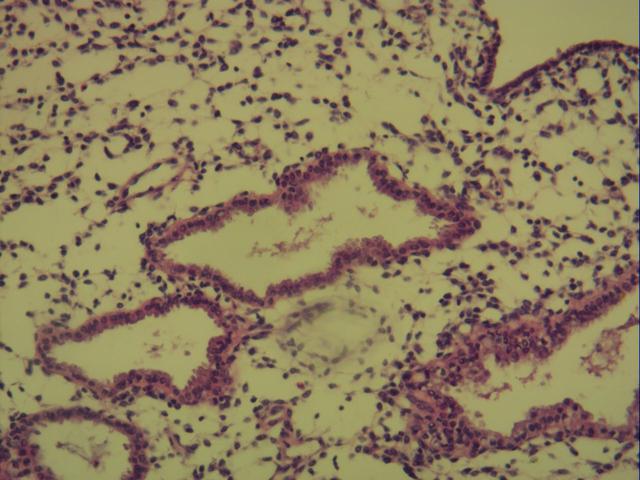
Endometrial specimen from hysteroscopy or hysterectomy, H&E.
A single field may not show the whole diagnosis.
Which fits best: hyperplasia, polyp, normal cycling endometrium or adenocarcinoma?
Normal cycling endometrium.
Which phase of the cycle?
Secretory.